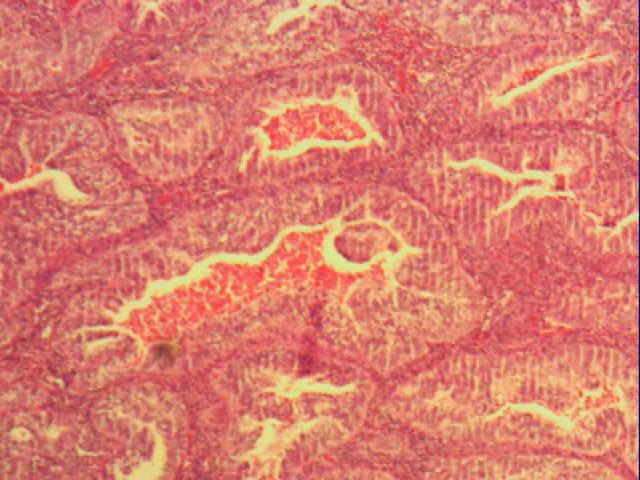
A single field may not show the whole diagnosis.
Endometrium, H&E.
The tissue shows endometrial hyperplasia, complex pattern.